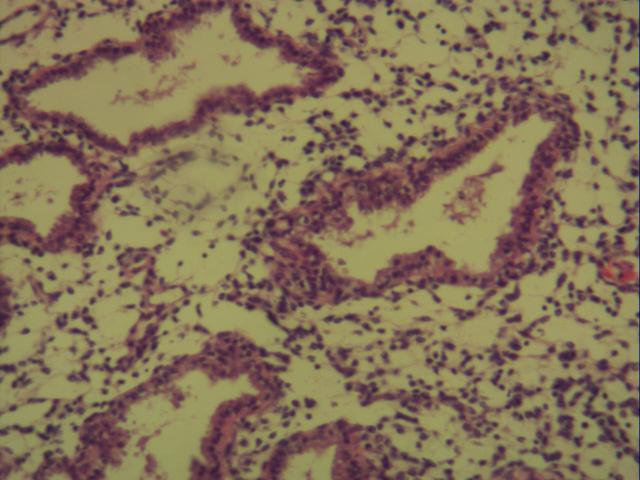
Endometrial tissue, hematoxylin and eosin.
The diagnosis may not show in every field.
Impression: normal secretory endometrium.